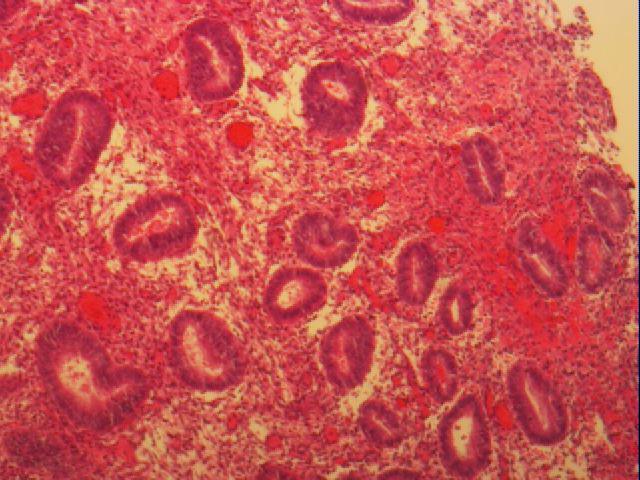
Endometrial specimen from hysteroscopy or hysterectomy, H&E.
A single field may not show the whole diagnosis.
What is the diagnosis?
Proliferative-phase endometrium.